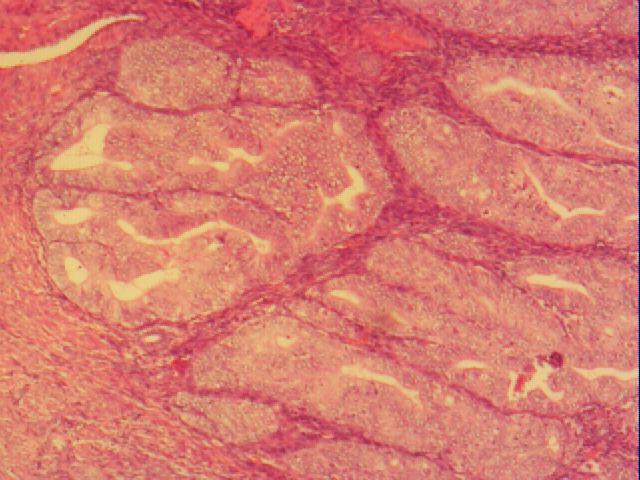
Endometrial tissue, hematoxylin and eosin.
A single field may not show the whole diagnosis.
The tissue shows endometrial adenocarcinoma.